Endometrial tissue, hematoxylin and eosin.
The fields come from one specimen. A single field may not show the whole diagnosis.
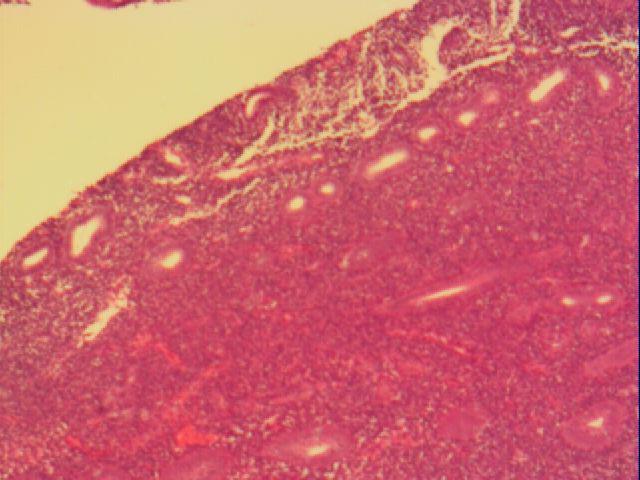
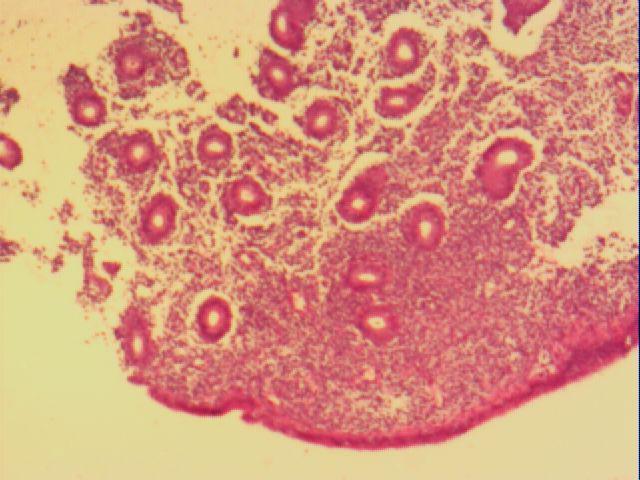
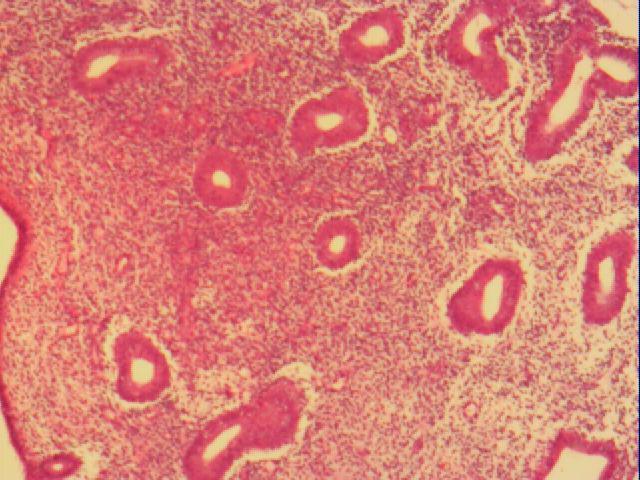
Diagnosis: benign endometrial polyp.